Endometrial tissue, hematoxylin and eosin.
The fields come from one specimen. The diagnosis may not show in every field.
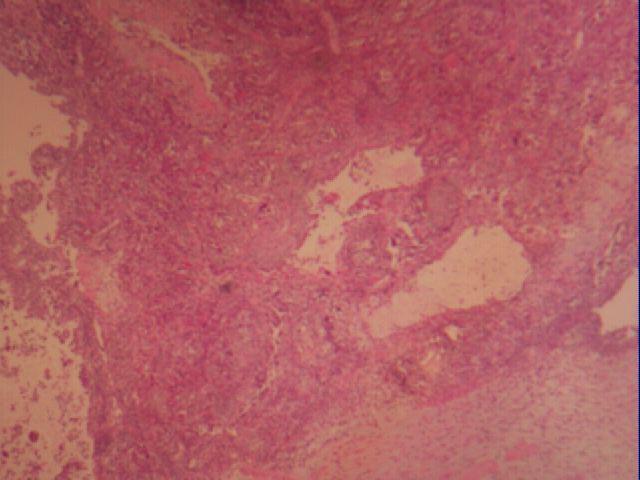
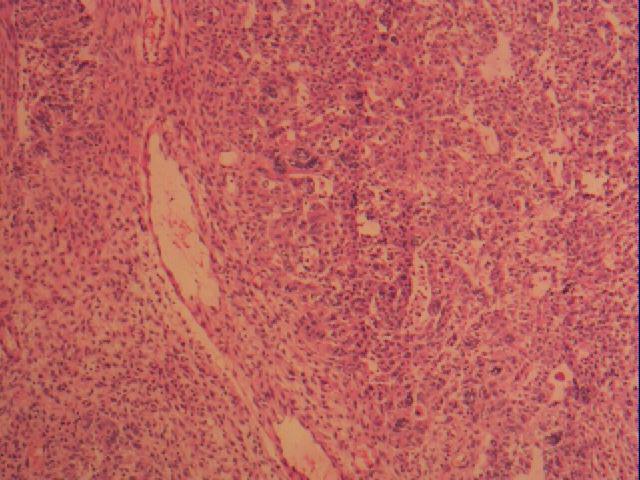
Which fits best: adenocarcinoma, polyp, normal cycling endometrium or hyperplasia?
Adenocarcinoma.